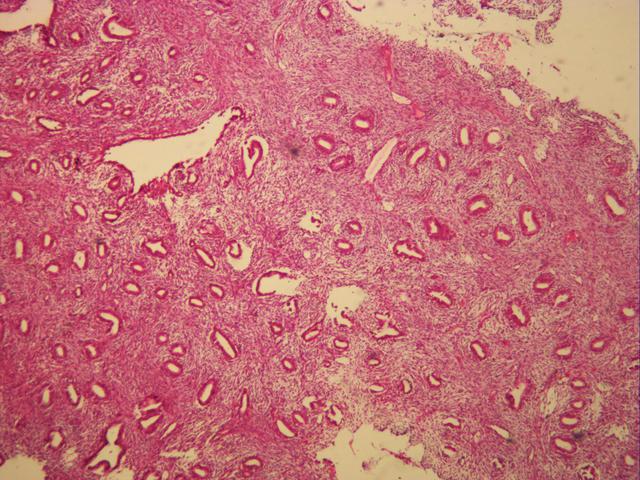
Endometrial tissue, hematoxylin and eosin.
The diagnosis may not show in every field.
Diagnosis: proliferative-phase endometrium.